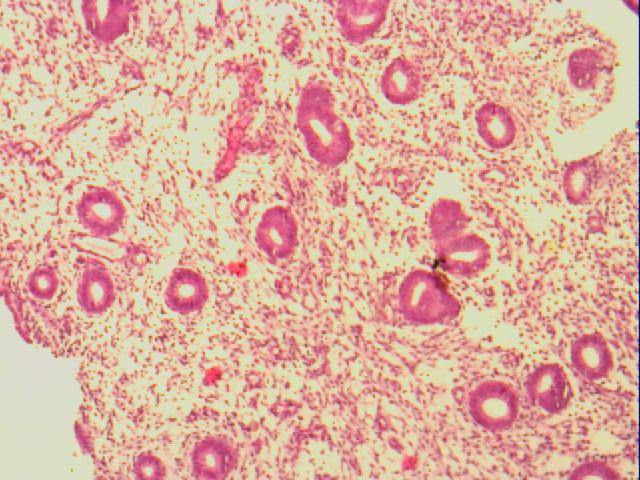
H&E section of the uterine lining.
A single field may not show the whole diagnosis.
The tissue shows normal proliferative endometrium.